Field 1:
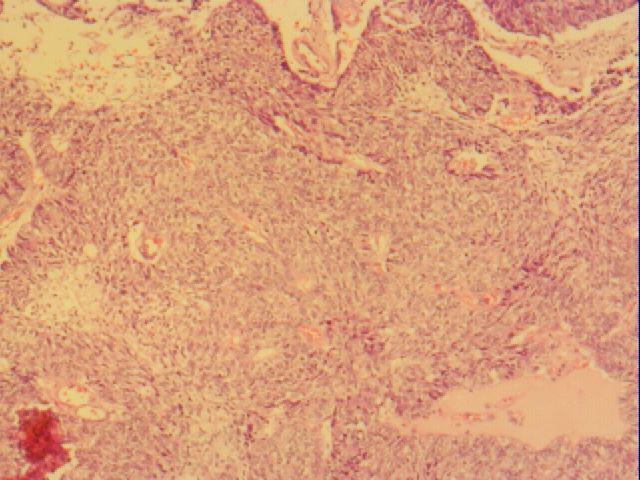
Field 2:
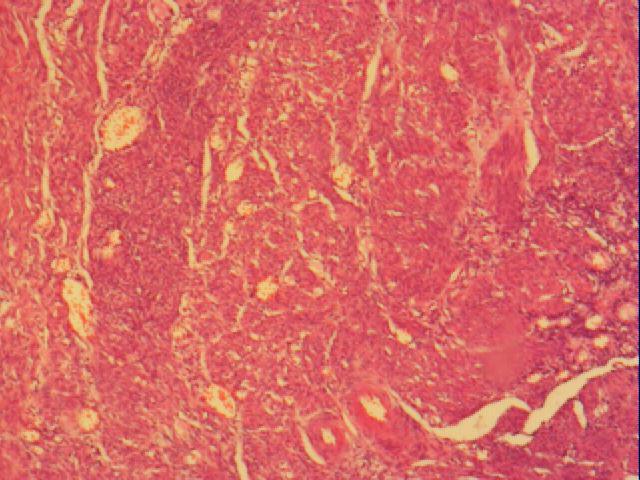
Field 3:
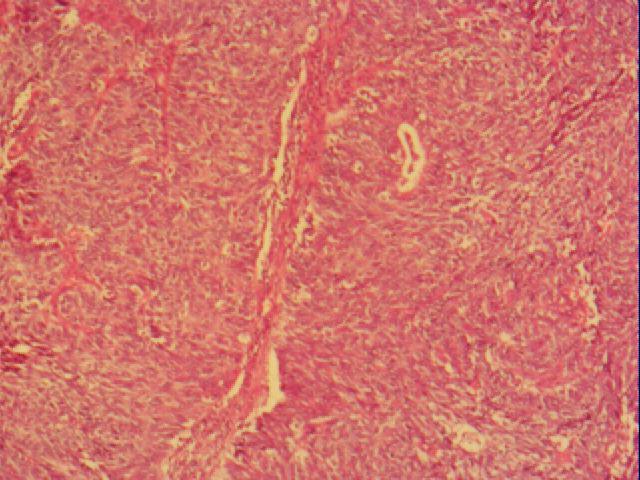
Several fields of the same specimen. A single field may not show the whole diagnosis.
H&E section of the uterine lining.
Impression: adenocarcinoma of the endometrium.